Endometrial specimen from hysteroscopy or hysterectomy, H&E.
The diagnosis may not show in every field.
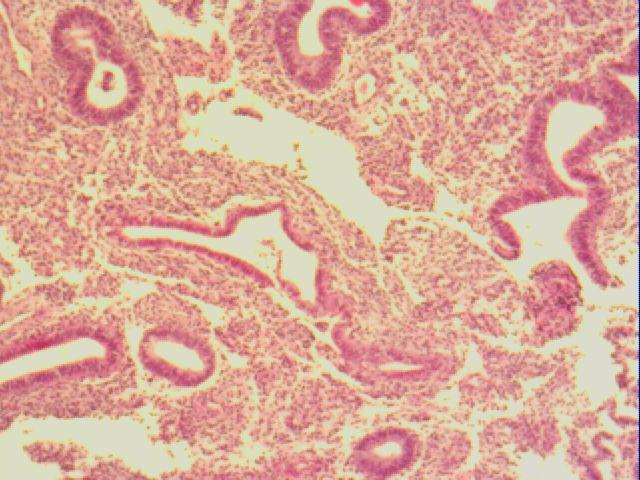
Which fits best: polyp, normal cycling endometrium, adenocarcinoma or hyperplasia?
Normal cycling endometrium.
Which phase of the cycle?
Proliferative.